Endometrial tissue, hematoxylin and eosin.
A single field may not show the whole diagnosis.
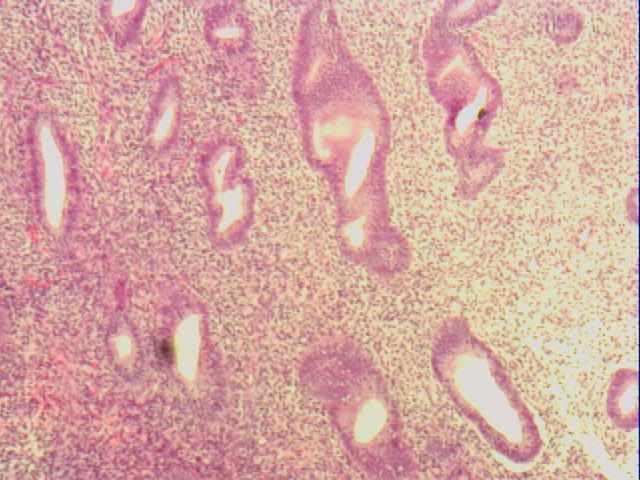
Diagnosis: normal endometrium, proliferative (follicular) phase.